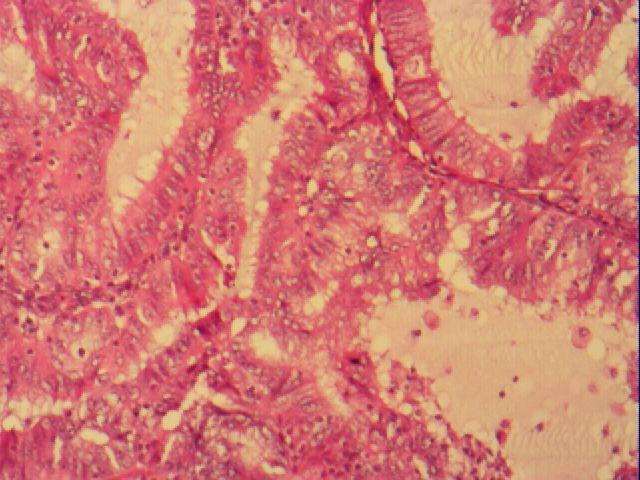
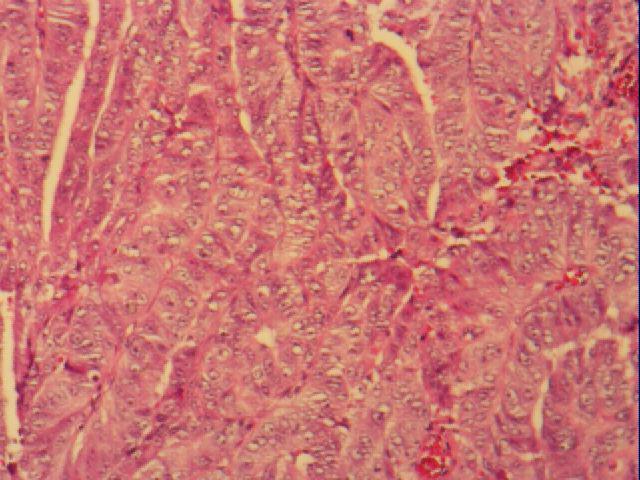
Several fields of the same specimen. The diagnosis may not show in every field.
H&E section of the uterine lining.
Appearances are of endometrial adenocarcinoma.